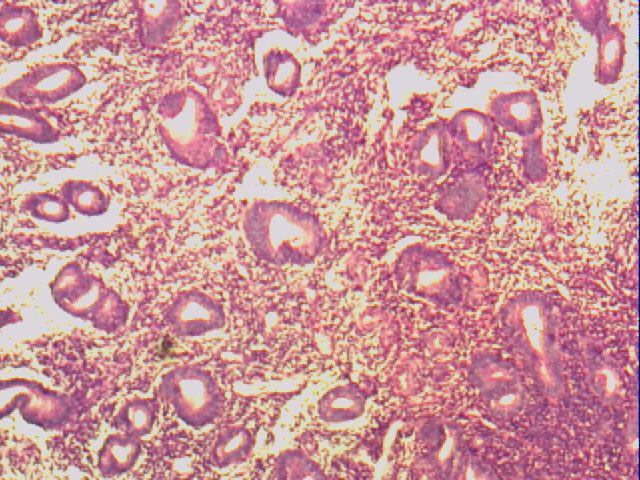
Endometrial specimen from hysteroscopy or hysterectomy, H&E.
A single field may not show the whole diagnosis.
Impression: benign endometrial polyp.